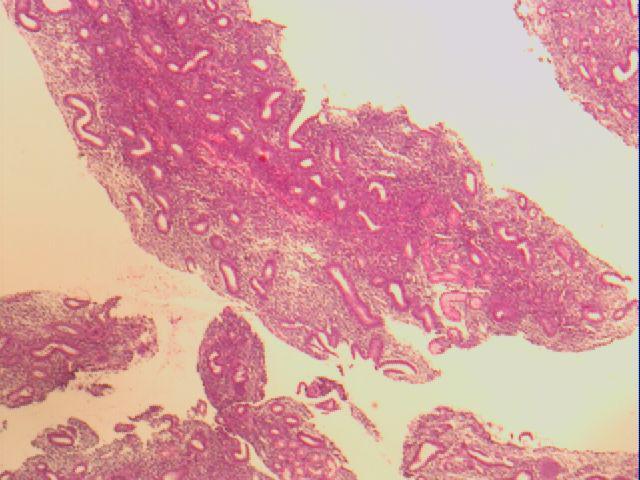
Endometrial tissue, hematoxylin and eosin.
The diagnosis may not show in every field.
The tissue shows a benign endometrial polyp.